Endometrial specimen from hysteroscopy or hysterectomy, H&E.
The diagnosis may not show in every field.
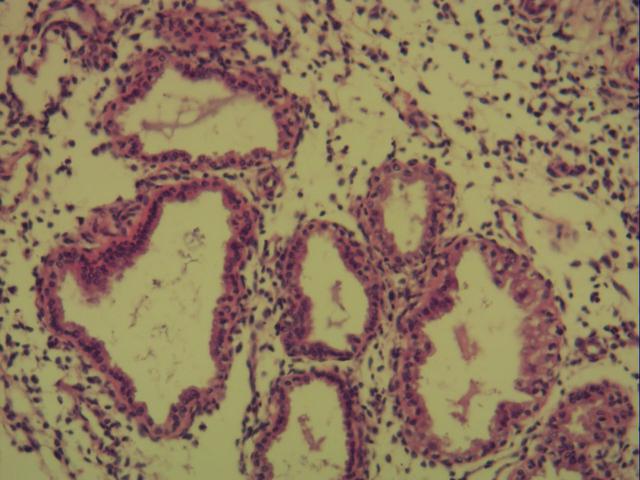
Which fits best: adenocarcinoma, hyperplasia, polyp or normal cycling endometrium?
Normal cycling endometrium.
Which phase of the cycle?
Secretory.